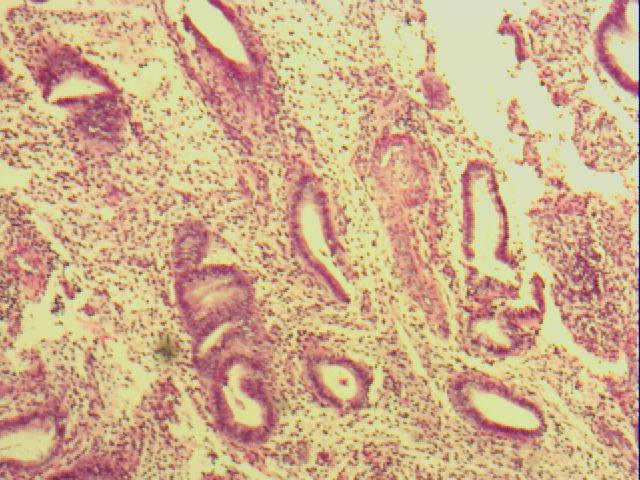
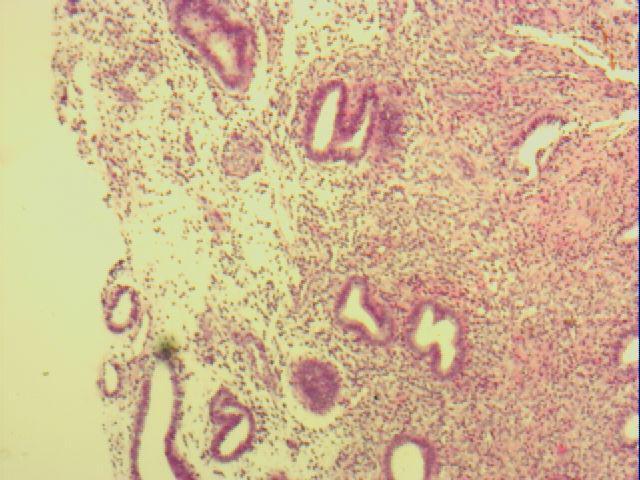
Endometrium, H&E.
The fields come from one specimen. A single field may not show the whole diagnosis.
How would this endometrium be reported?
Benign endometrial polyp.